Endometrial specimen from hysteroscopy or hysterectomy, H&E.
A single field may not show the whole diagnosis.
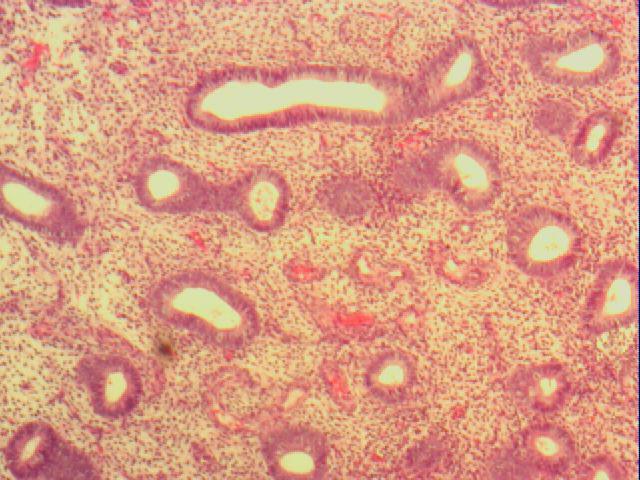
Diagnosis: normal endometrium, proliferative (follicular) phase.